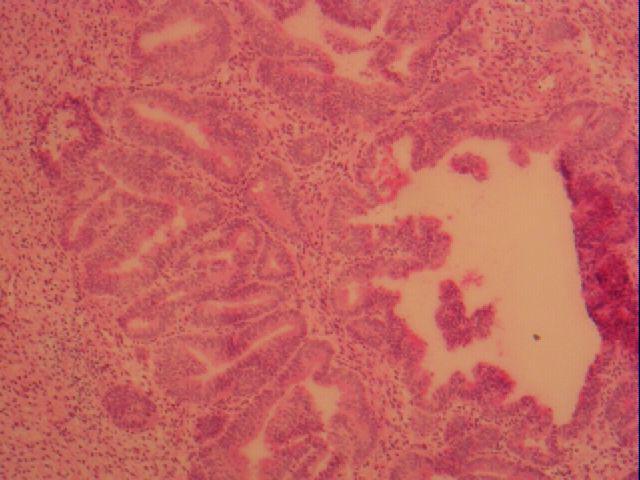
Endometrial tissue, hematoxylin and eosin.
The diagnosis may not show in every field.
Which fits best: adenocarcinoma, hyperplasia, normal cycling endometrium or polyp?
Adenocarcinoma.